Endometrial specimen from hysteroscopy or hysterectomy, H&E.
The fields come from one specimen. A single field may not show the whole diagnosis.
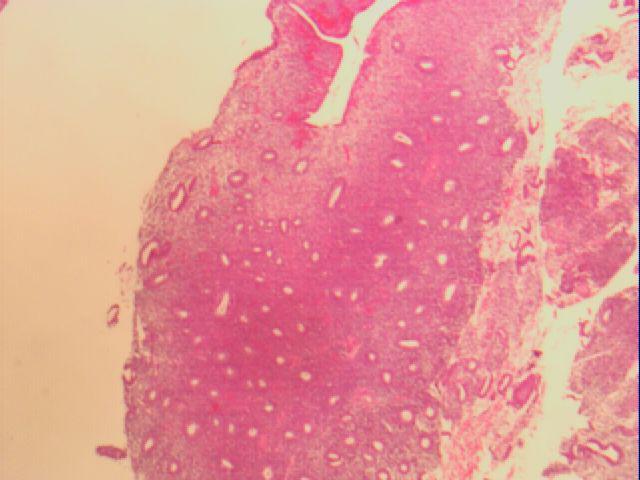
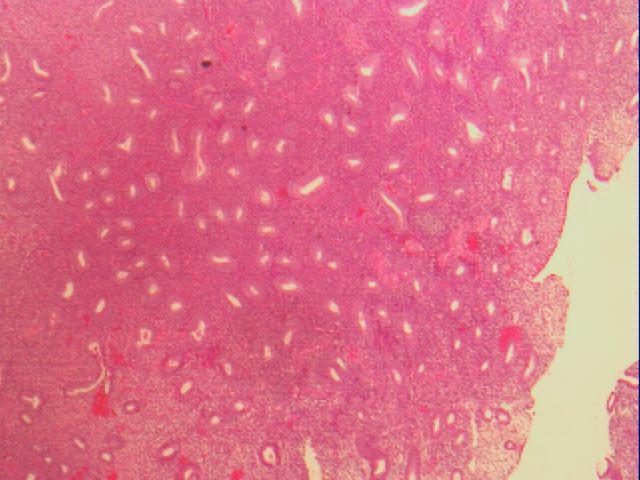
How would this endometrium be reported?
Benign endometrial polyp.